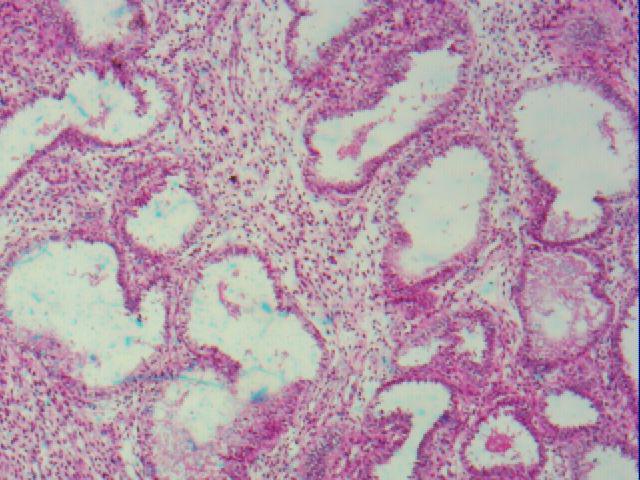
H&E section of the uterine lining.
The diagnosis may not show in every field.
Appearances are of normal secretory endometrium.